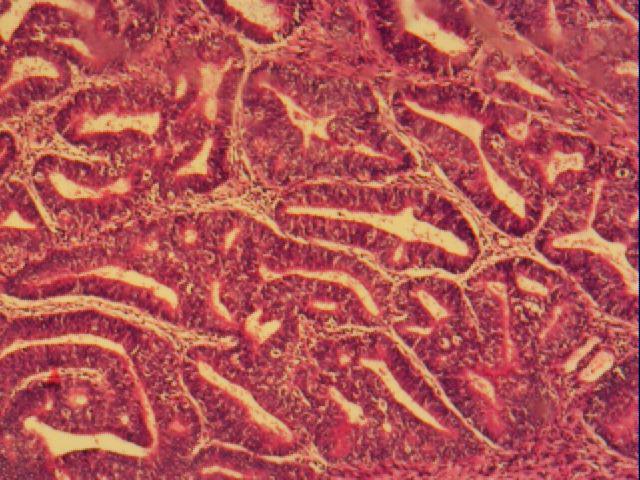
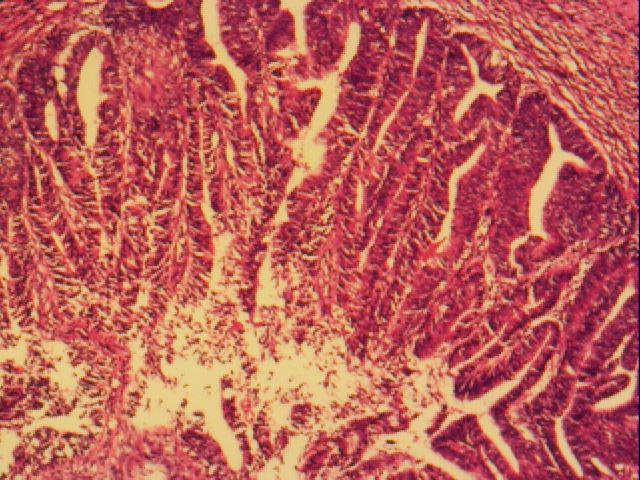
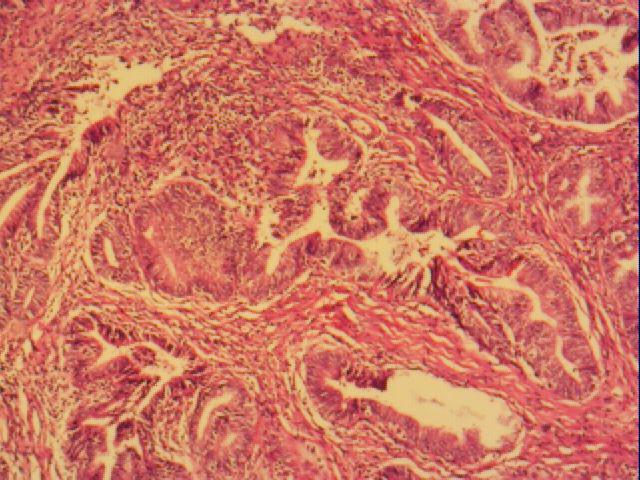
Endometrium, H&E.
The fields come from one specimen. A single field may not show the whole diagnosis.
Impression: adenocarcinoma of the endometrium.